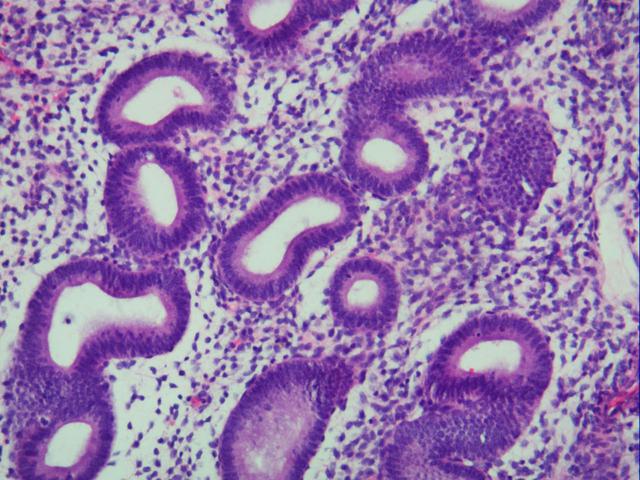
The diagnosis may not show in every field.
Endometrial specimen from hysteroscopy or hysterectomy, H&E.
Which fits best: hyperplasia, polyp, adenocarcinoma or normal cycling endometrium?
Normal cycling endometrium.
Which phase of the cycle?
Proliferative.